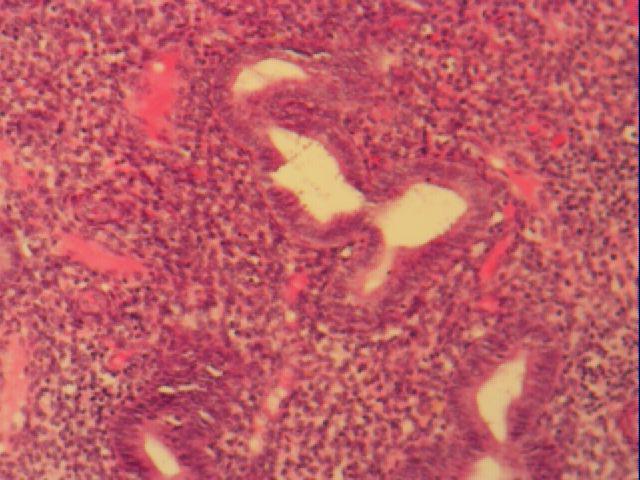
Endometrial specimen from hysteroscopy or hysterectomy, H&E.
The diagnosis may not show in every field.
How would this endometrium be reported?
Endometrial polyp.